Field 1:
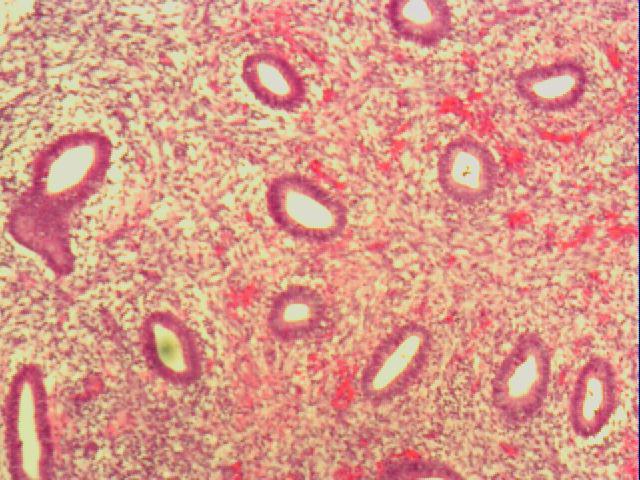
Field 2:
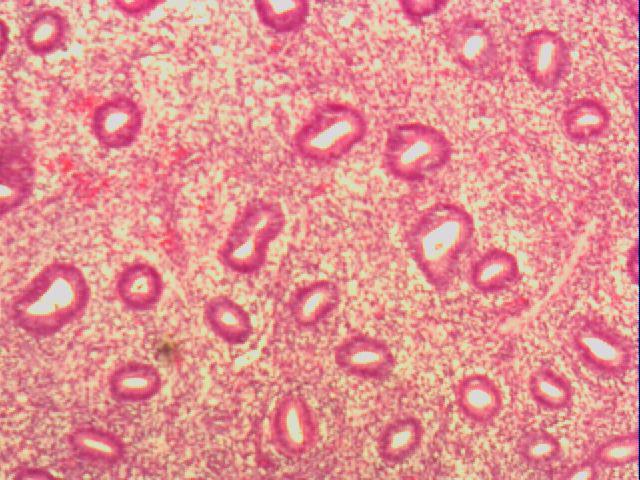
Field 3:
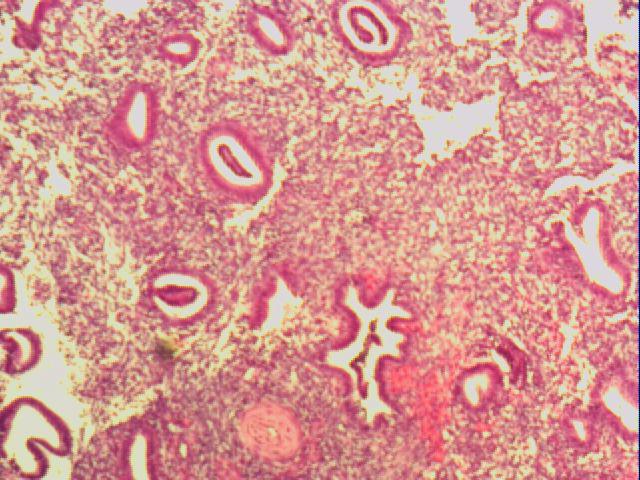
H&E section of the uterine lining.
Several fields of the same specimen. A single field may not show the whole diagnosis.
The findings are those of an endometrial polyp.